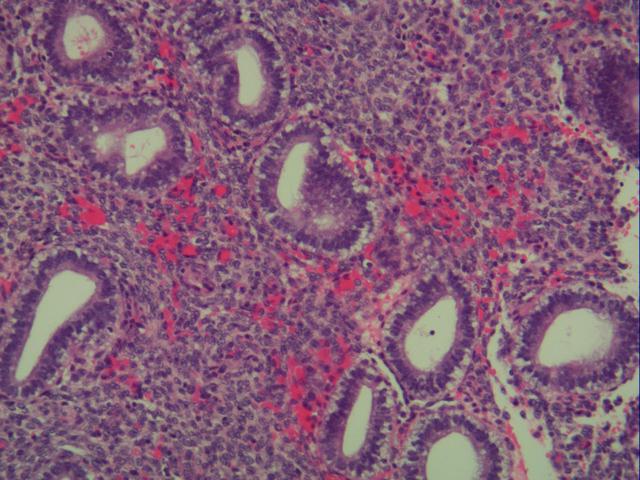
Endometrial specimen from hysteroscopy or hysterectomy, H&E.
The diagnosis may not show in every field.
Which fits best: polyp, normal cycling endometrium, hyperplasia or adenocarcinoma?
Normal cycling endometrium.
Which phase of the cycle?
Secretory.